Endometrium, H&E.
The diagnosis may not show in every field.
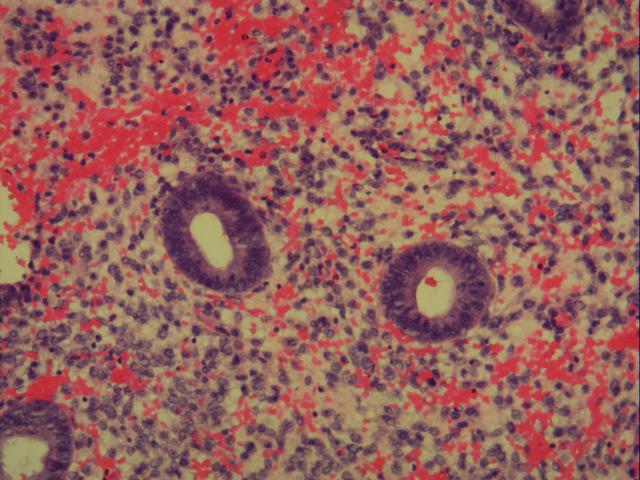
The tissue shows normal proliferative endometrium.